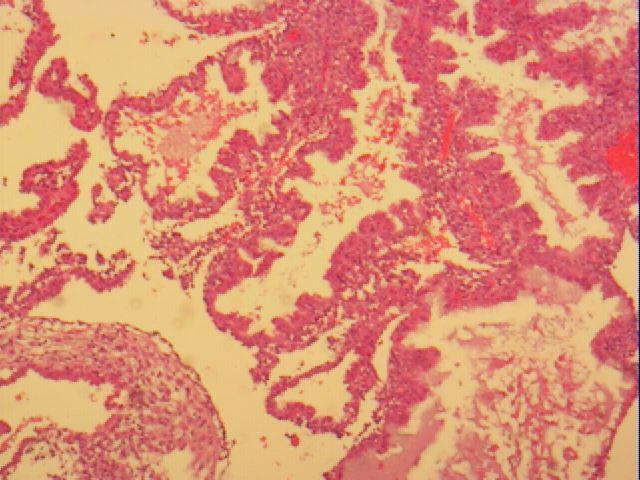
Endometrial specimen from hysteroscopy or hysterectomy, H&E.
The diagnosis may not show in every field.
The tissue shows secretory-phase endometrium.